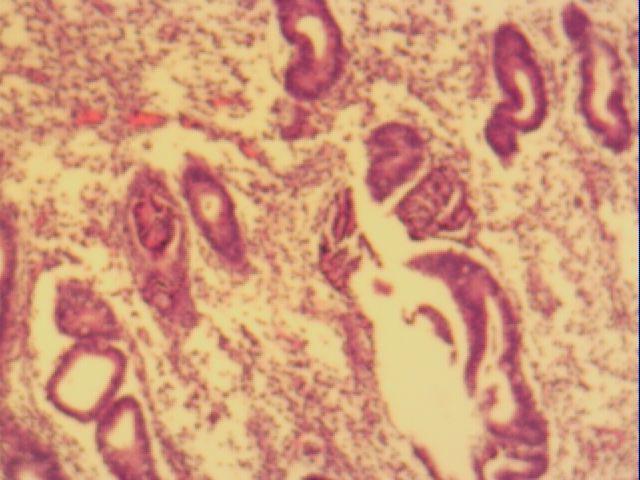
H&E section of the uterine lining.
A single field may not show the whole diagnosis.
Diagnosis: benign endometrial polyp.